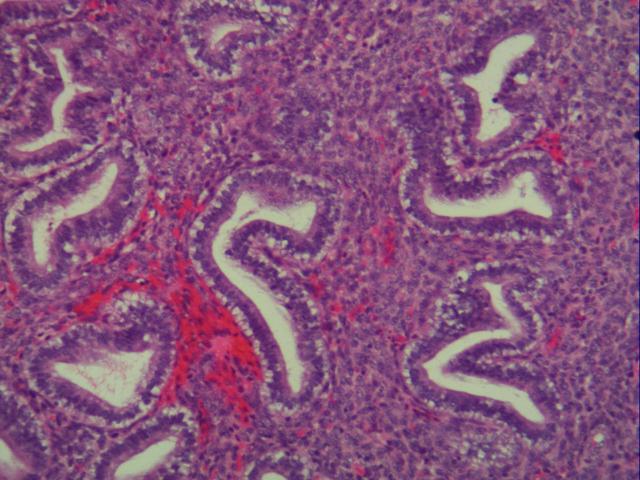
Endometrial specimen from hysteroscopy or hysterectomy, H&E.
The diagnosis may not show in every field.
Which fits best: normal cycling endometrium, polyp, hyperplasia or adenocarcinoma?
Normal cycling endometrium.
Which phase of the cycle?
Secretory.